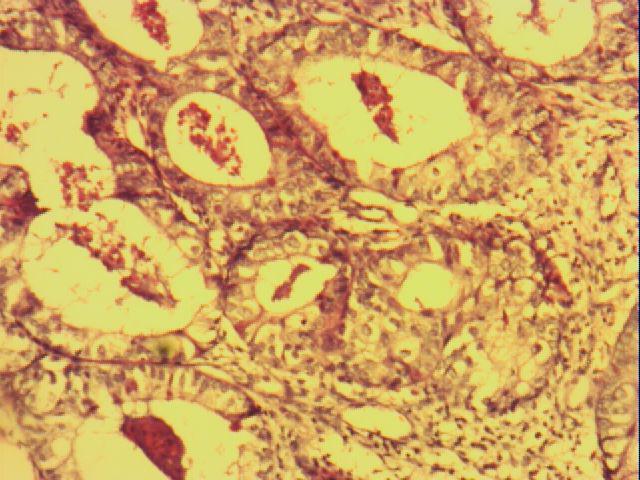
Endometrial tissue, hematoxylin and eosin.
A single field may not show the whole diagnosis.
The findings are those of endometrial hyperplasia, complex pattern.